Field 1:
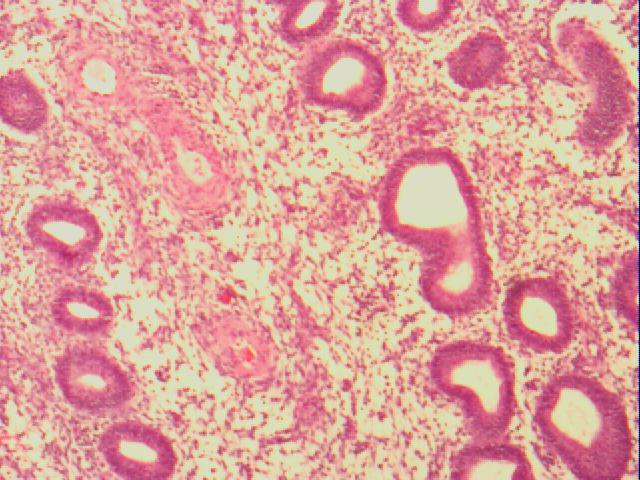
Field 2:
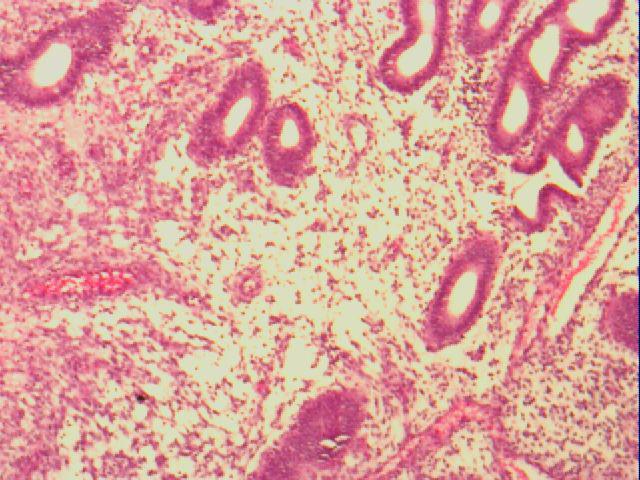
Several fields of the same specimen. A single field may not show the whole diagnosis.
Endometrial tissue, hematoxylin and eosin.
The tissue shows an endometrial polyp.